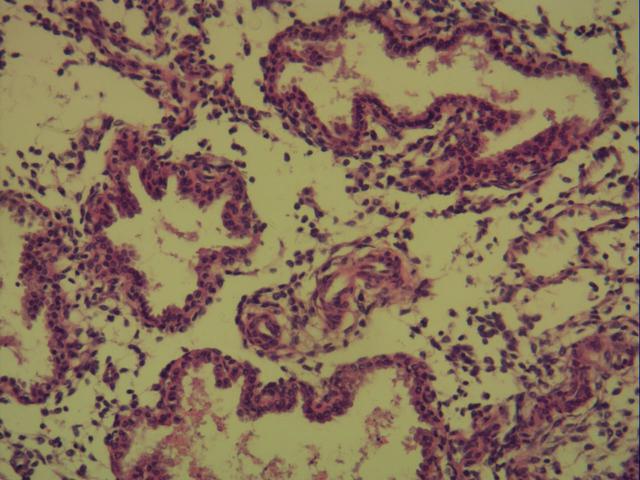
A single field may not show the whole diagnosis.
H&E section of the uterine lining.
Impression: normal endometrium, secretory (luteal) phase.